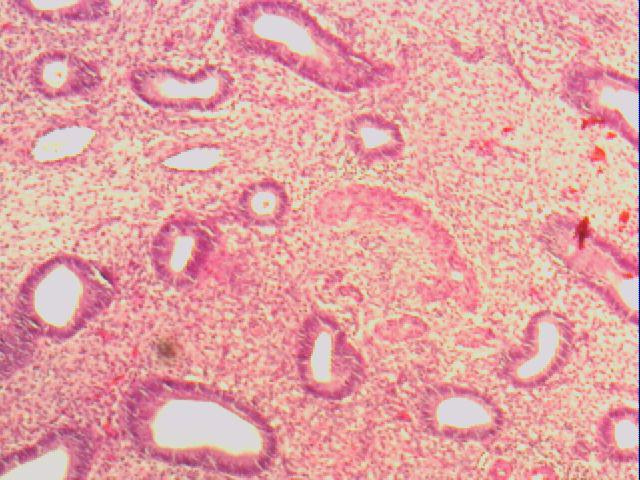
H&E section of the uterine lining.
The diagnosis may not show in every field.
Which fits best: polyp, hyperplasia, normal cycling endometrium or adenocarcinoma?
Polyp.